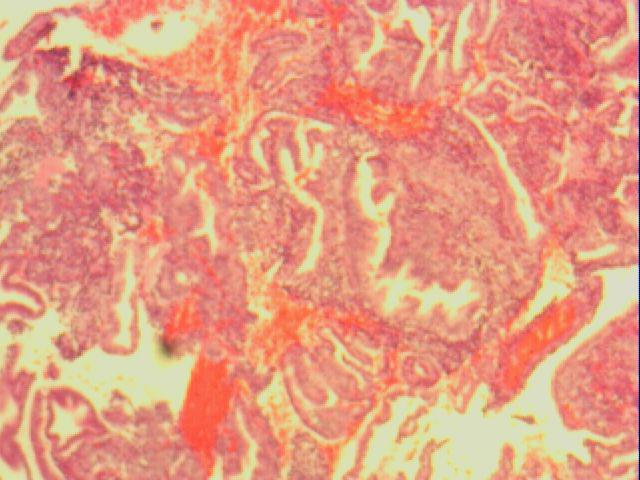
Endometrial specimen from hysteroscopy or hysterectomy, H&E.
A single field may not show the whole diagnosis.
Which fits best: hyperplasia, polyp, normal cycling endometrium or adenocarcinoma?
Normal cycling endometrium.
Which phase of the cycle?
Secretory.